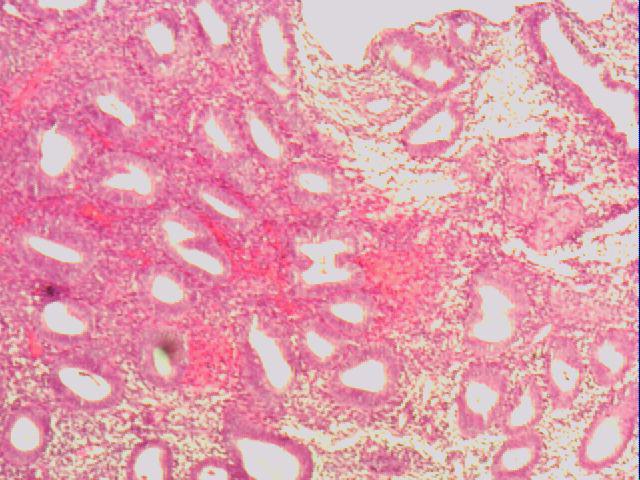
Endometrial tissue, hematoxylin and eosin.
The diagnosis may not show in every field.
The findings are those of normal proliferative endometrium.